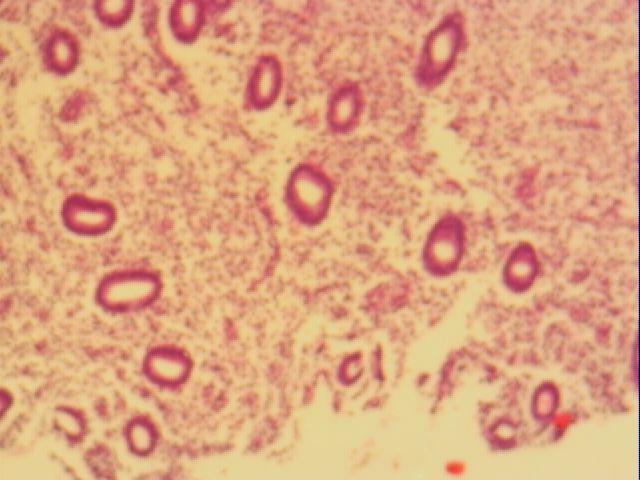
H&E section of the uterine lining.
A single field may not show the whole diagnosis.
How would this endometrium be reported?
Proliferative-phase endometrium.